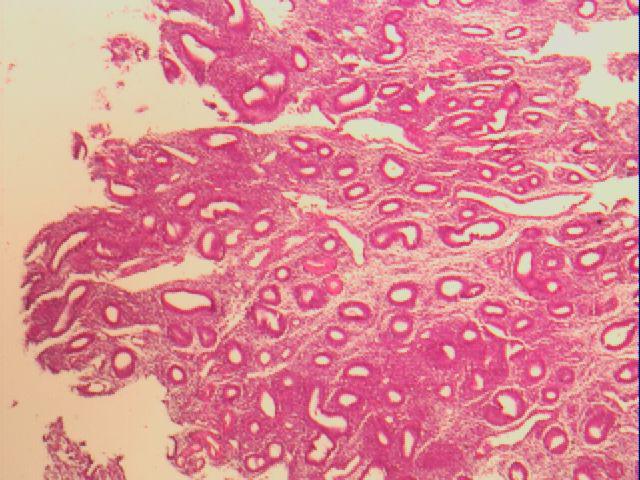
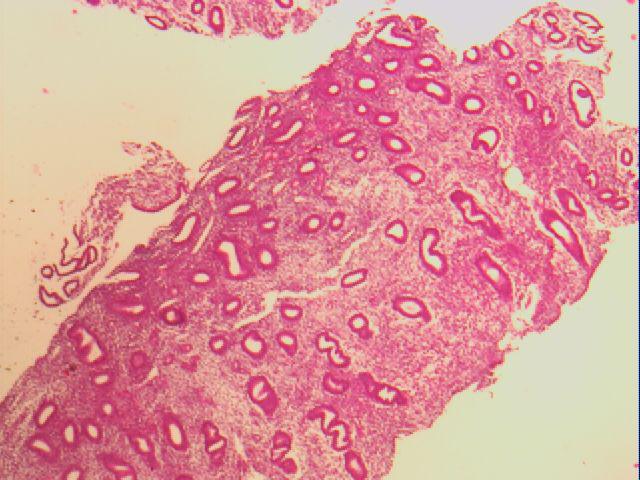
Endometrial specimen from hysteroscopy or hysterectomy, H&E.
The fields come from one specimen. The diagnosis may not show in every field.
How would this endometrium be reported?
Benign endometrial polyp.